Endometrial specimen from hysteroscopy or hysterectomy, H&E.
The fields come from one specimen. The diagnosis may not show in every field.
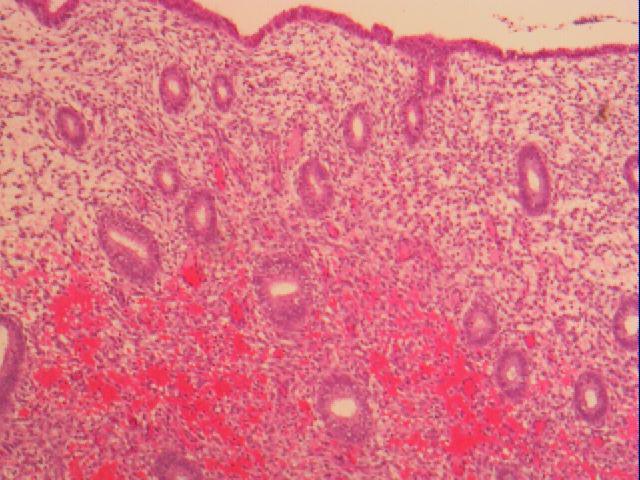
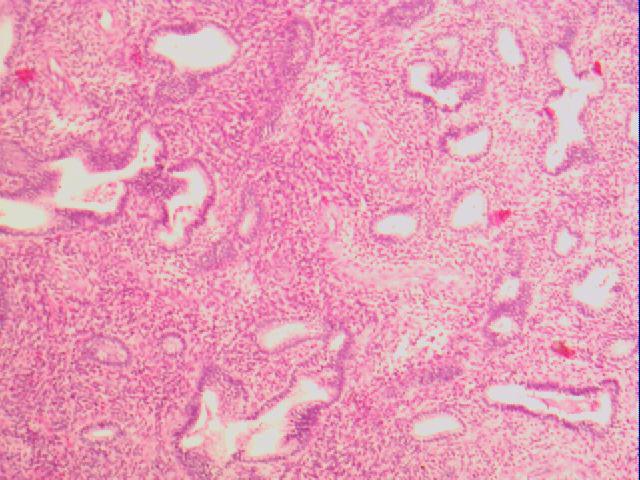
The findings are those of proliferative-phase endometrium.